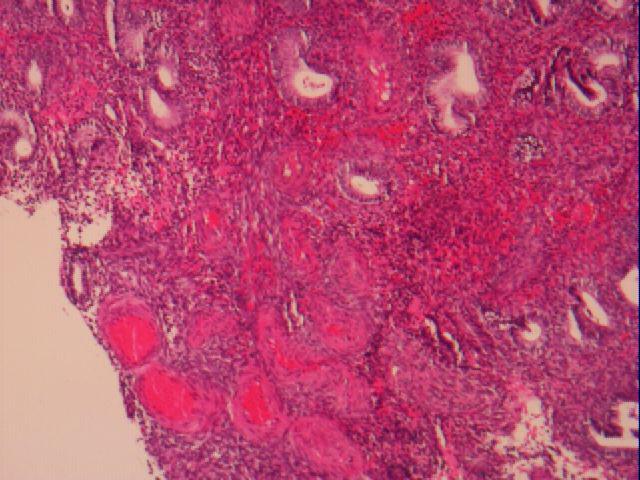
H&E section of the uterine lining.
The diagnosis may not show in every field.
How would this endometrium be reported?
Benign endometrial polyp.